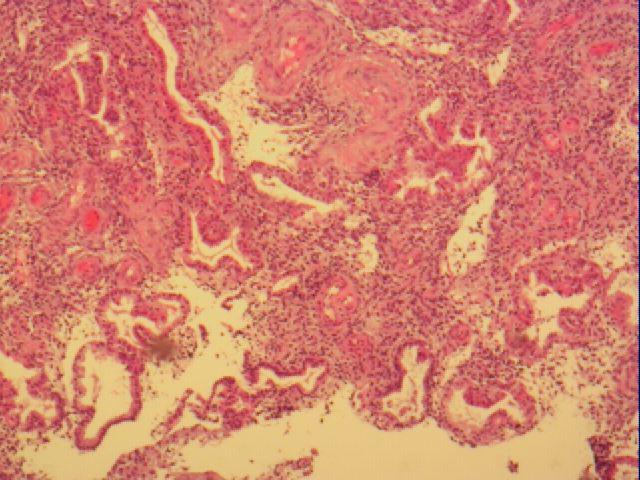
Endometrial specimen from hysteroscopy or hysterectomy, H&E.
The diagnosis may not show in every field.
Impression: normal secretory endometrium.